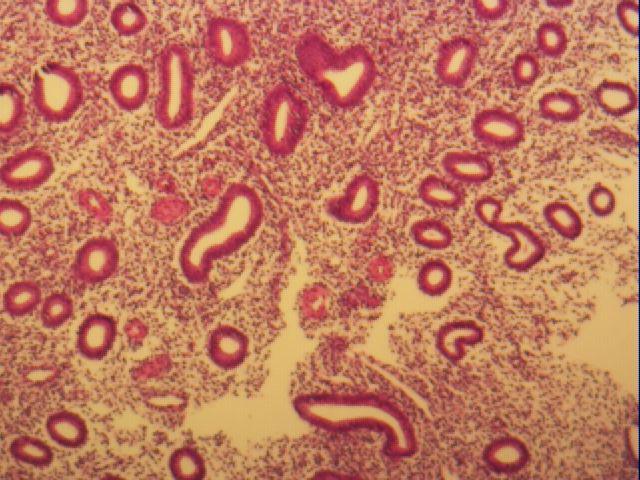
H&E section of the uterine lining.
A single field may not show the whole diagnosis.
The findings are those of proliferative-phase endometrium.